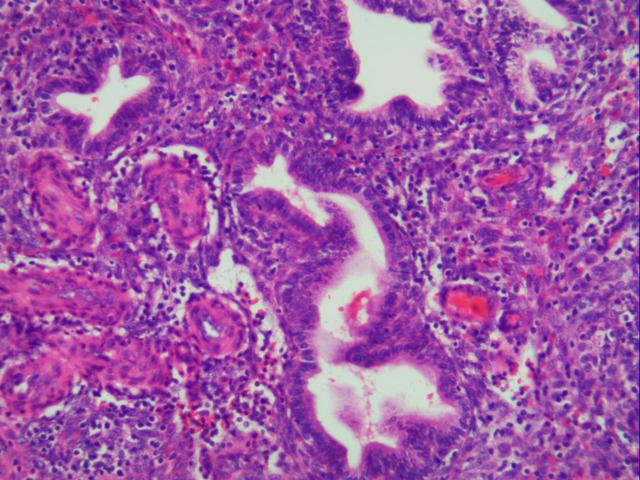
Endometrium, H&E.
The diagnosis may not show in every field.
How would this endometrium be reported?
Endometrial polyp.